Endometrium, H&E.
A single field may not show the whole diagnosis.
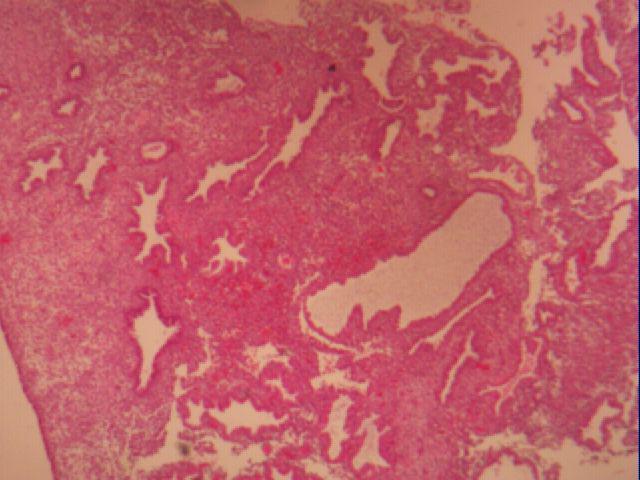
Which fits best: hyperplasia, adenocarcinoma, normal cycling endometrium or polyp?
Normal cycling endometrium.
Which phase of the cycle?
Secretory.